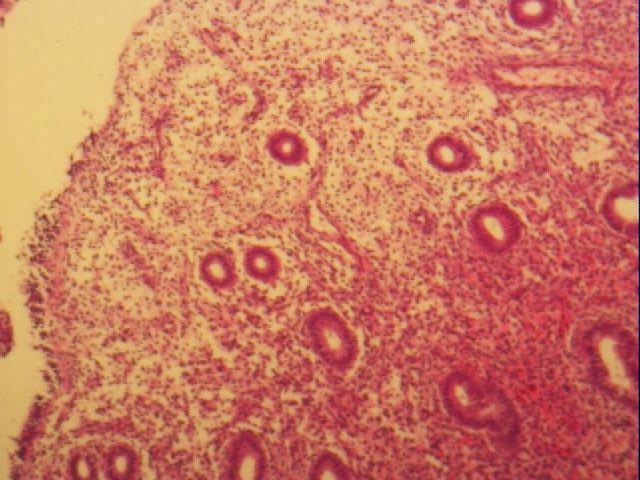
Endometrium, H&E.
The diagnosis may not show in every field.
Impression: proliferative-phase endometrium.